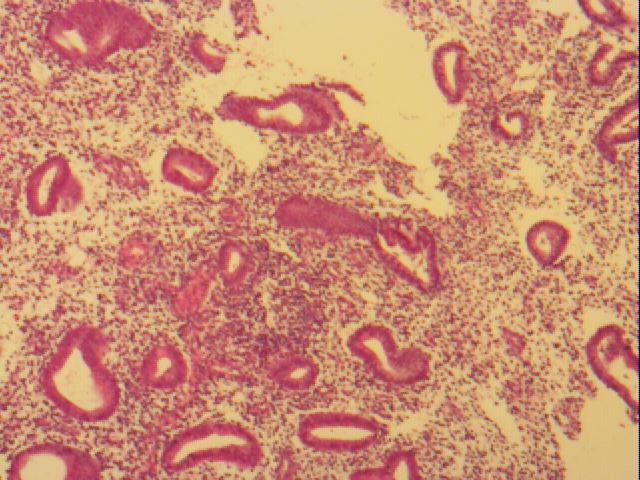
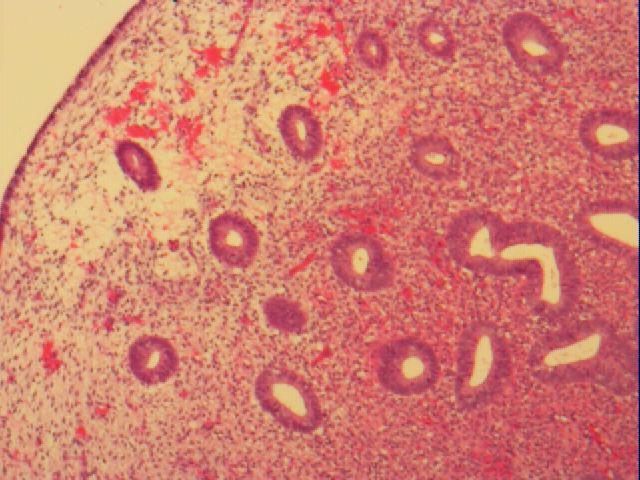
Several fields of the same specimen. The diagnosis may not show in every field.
Endometrial tissue, hematoxylin and eosin.
Impression: normal proliferative endometrium.